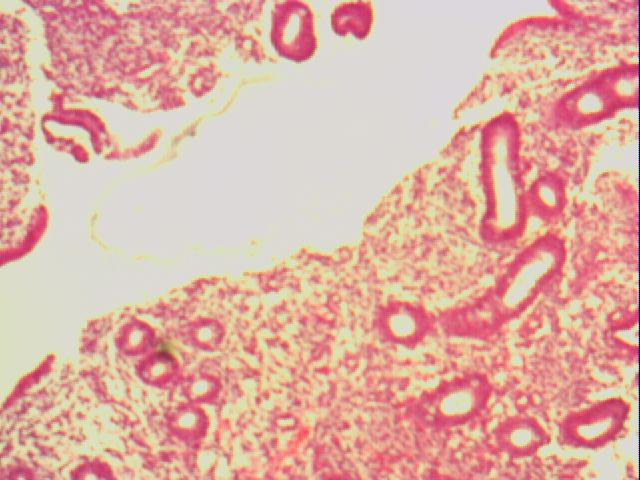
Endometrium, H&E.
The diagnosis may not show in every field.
The findings are those of an endometrial polyp.